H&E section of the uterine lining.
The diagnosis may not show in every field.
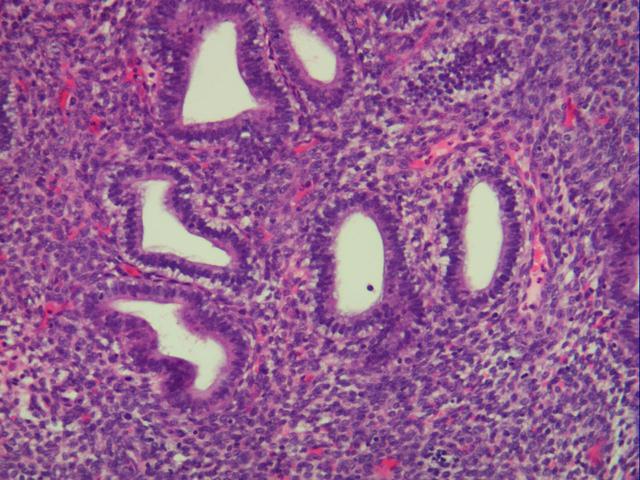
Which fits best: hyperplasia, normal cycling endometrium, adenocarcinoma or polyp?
Normal cycling endometrium.
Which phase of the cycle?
Secretory.